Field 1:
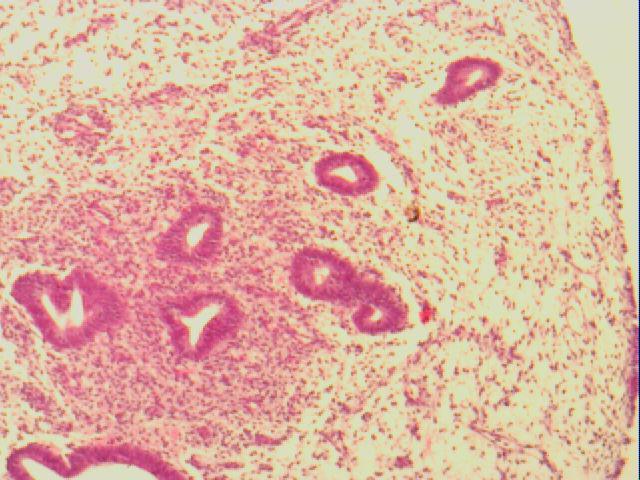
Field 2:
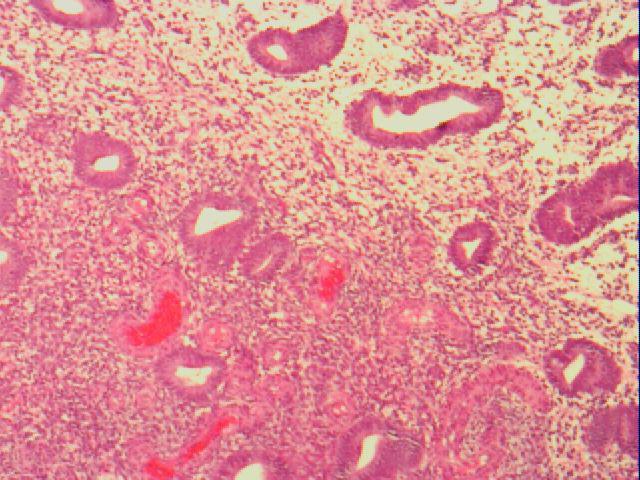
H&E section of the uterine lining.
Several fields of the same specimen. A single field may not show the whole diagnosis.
The findings are those of an endometrial polyp.